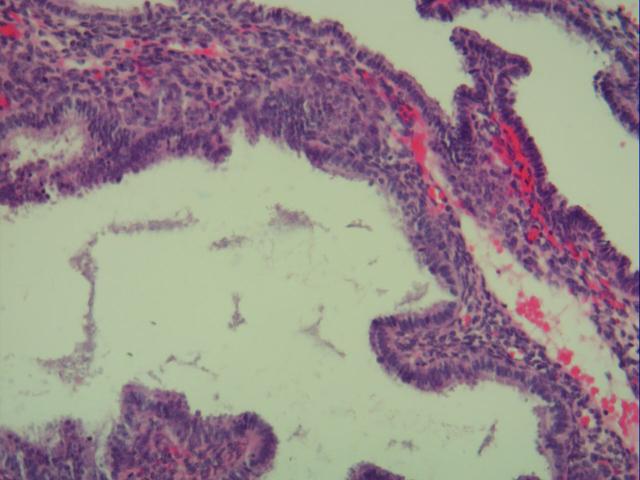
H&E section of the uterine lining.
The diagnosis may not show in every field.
Appearances are of secretory-phase endometrium.